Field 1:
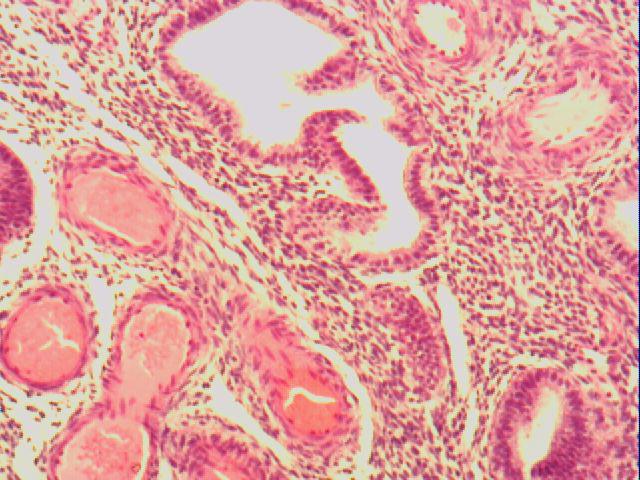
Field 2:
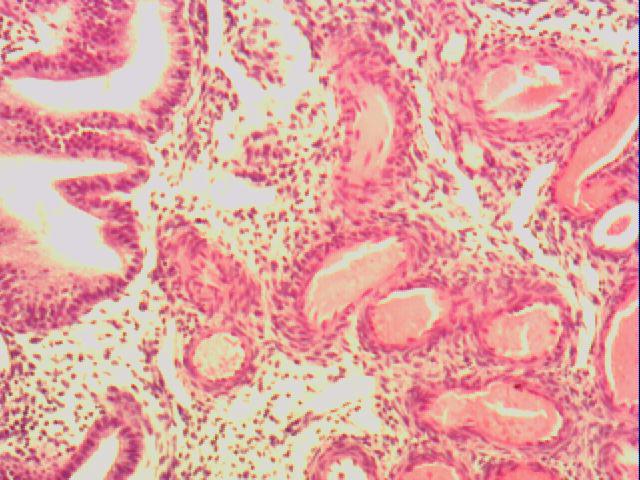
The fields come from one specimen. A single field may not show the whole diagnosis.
Endometrial specimen from hysteroscopy or hysterectomy, H&E.
The tissue shows a benign endometrial polyp.